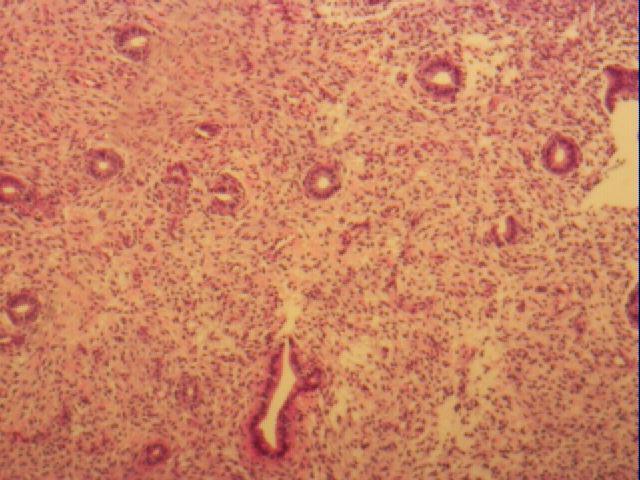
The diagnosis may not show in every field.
Endometrium, H&E.
Diagnosis: normal proliferative endometrium.